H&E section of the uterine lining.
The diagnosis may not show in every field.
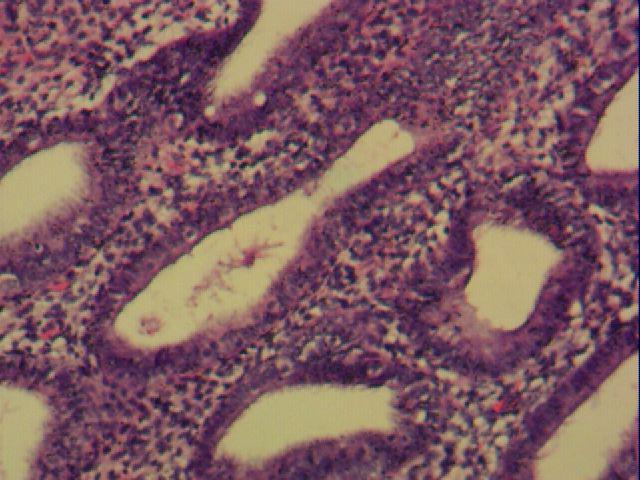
Diagnosis: normal endometrium, proliferative (follicular) phase.